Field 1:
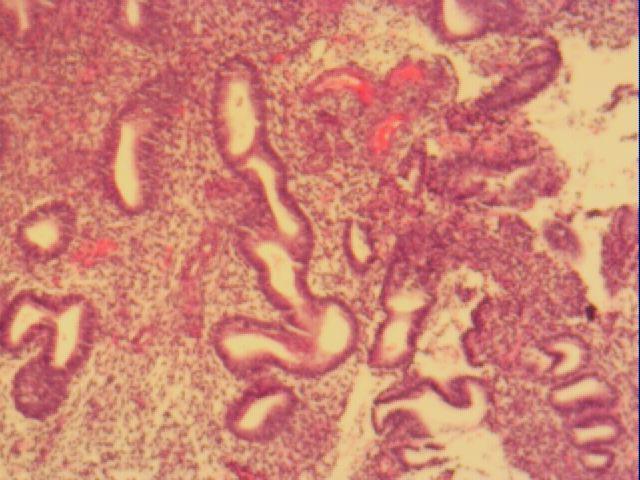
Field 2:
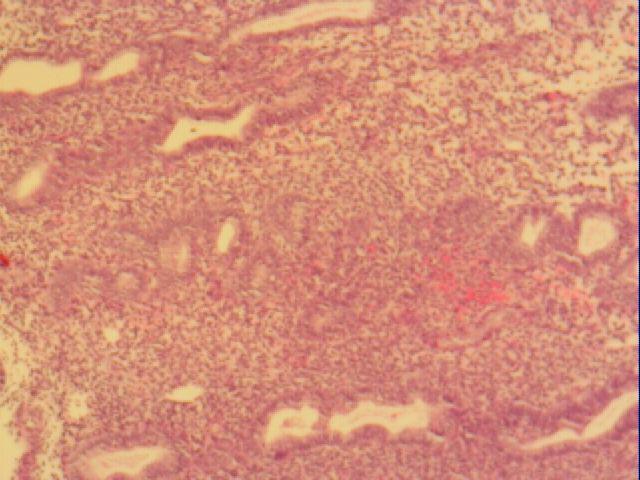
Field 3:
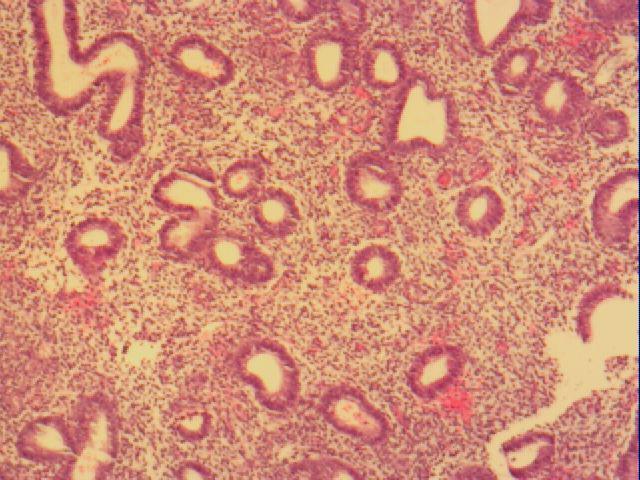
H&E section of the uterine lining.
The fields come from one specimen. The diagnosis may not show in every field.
Diagnosis: endometrial polyp.